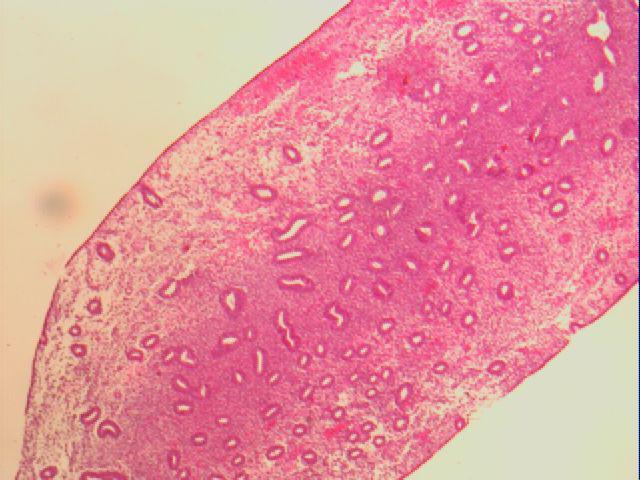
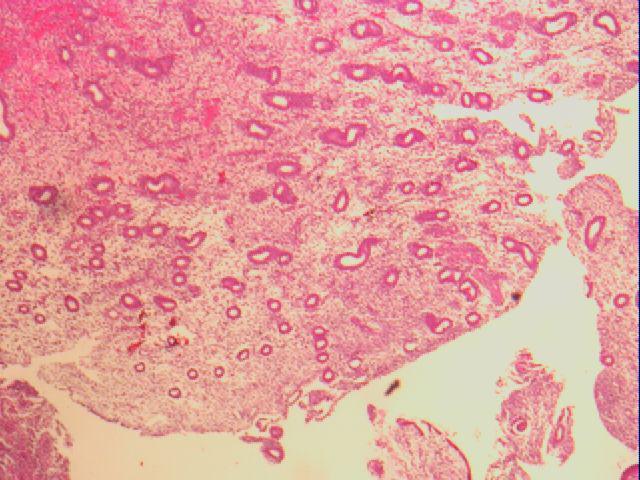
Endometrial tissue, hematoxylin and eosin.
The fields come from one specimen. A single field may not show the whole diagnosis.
Impression: normal endometrium, proliferative (follicular) phase.